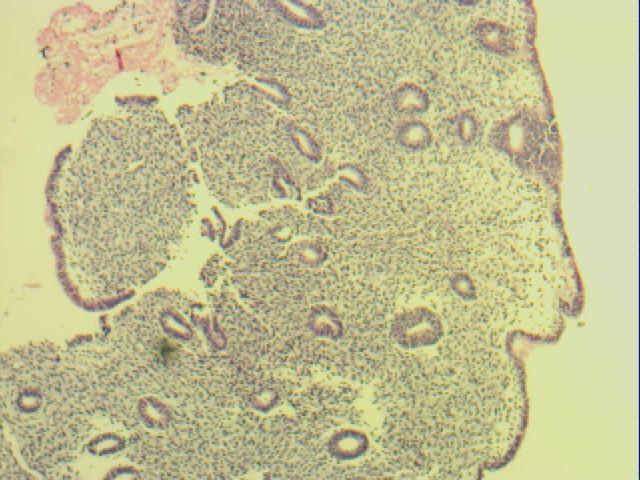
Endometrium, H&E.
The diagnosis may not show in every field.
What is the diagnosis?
Proliferative-phase endometrium.